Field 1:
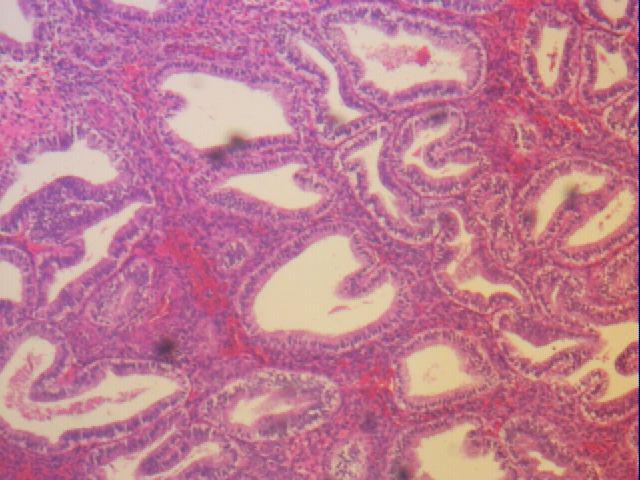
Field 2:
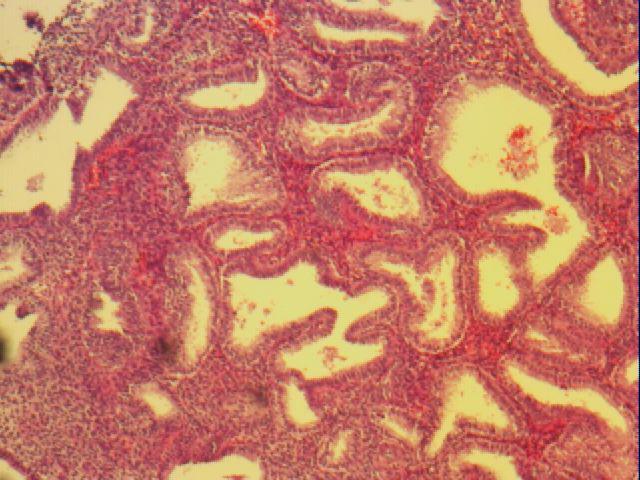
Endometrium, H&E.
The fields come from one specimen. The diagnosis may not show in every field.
Impression: normal secretory endometrium.